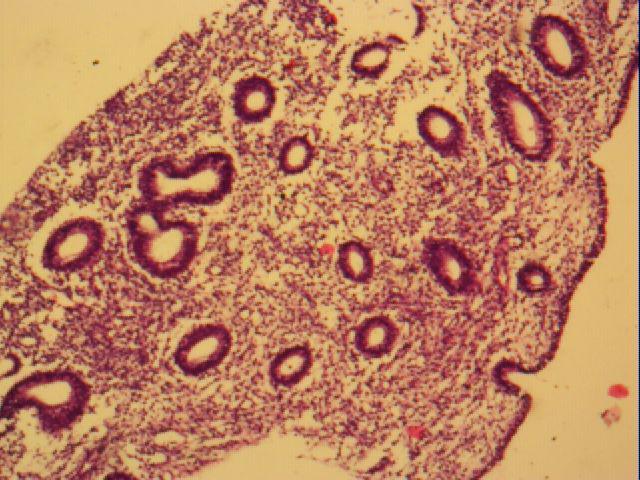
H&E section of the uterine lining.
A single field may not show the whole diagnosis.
Impression: normal proliferative endometrium.